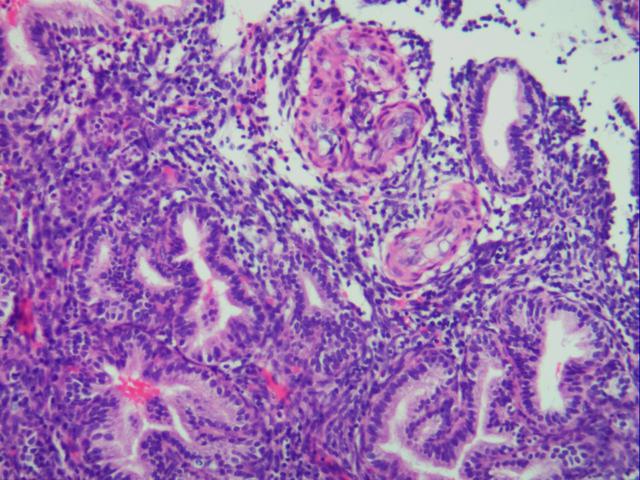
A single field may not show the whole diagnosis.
Endometrial tissue, hematoxylin and eosin.
Impression: benign endometrial polyp.